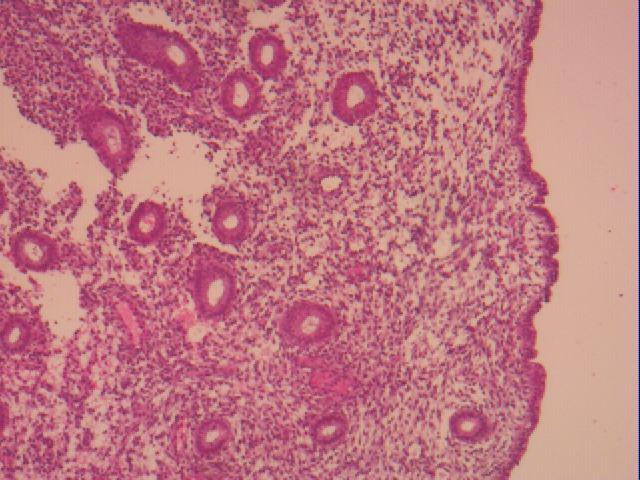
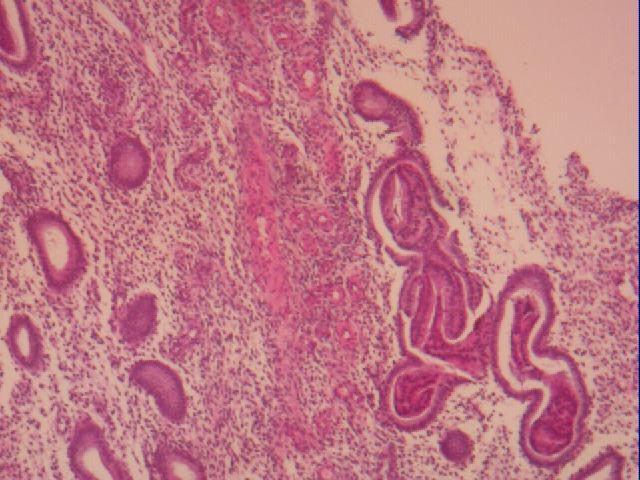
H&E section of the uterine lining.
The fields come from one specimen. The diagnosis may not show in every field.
The tissue shows a benign endometrial polyp.